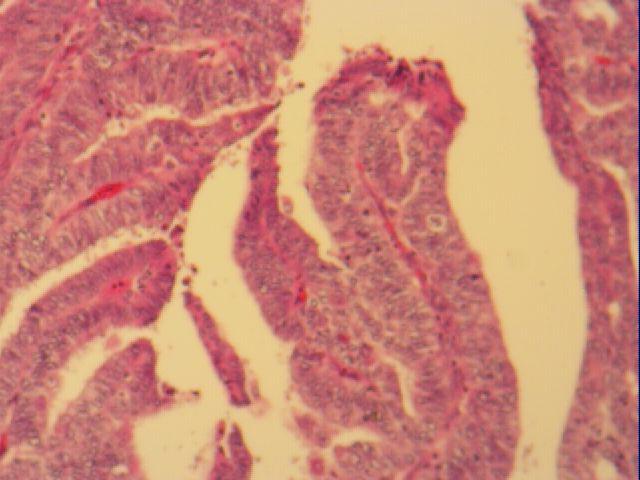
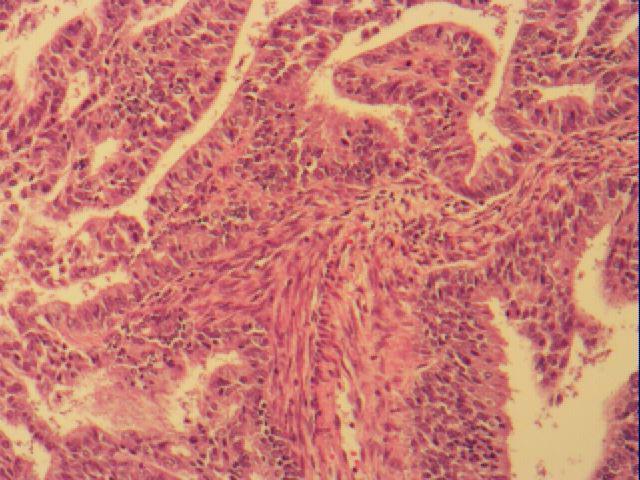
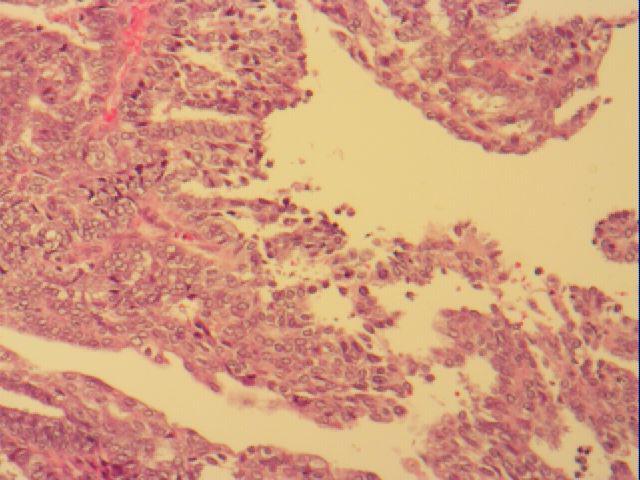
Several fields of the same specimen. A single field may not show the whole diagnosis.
Endometrial tissue, hematoxylin and eosin.
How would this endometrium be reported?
Endometrial adenocarcinoma.